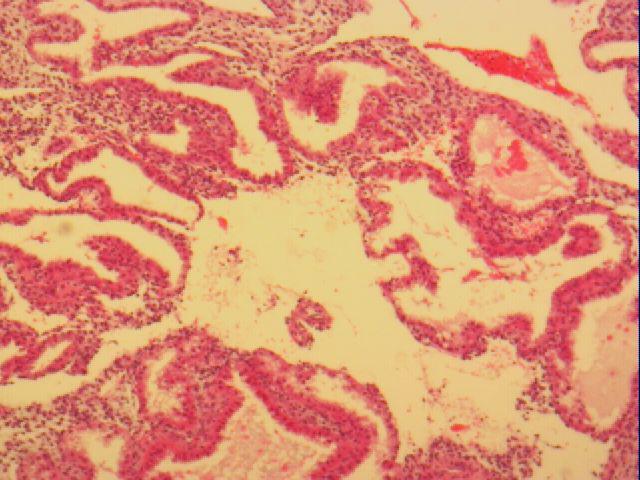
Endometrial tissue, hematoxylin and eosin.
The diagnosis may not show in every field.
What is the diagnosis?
Secretory-phase endometrium.